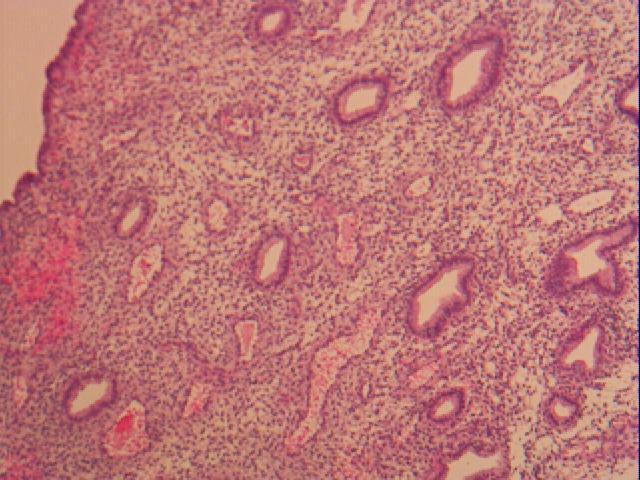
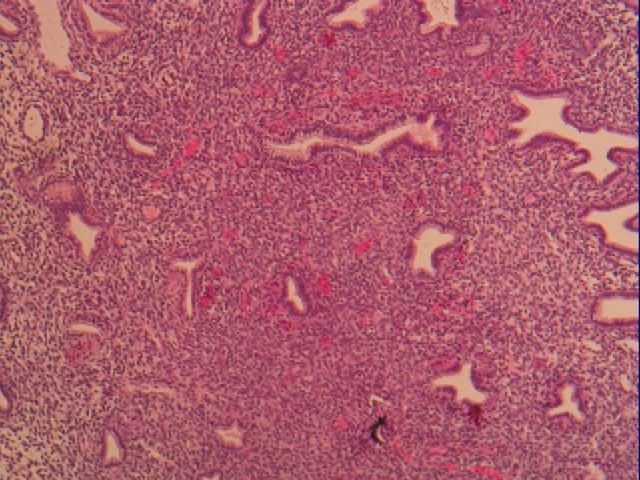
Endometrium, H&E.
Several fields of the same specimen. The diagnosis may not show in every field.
Impression: benign endometrial polyp.